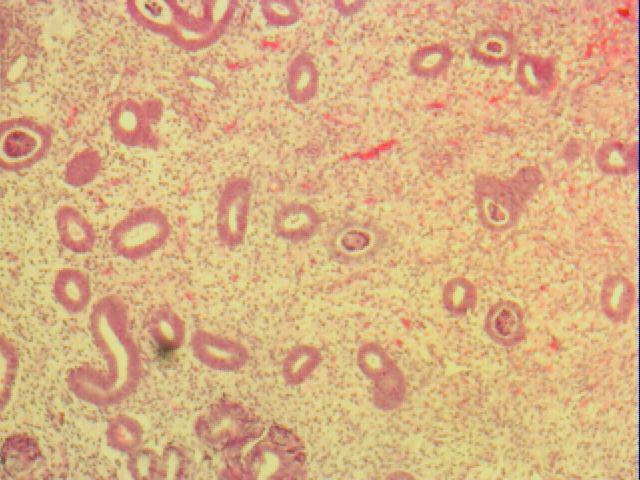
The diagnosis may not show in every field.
H&E section of the uterine lining.
Diagnosis: normal endometrium, proliferative (follicular) phase.